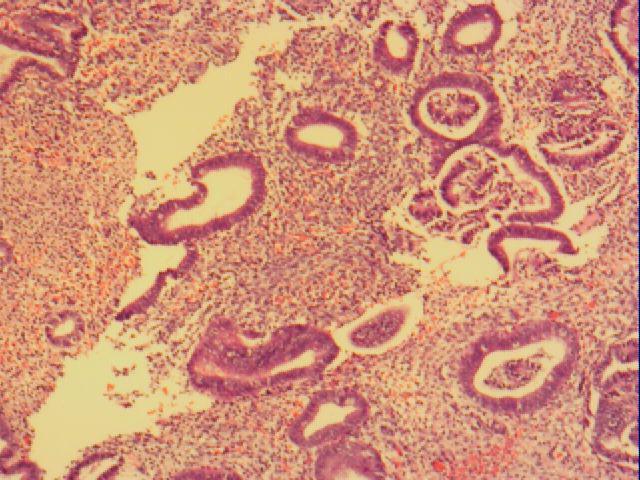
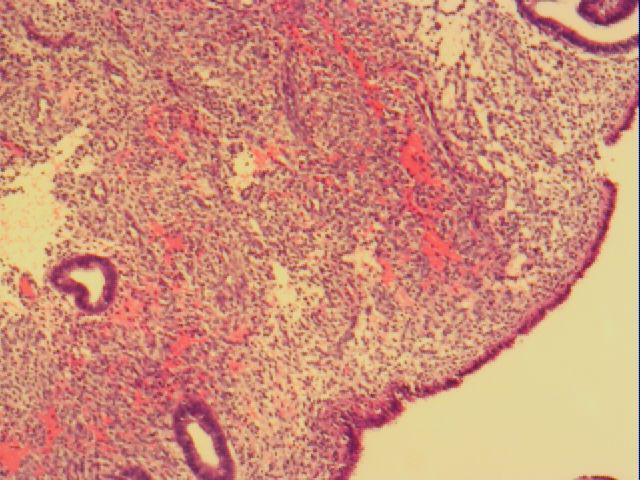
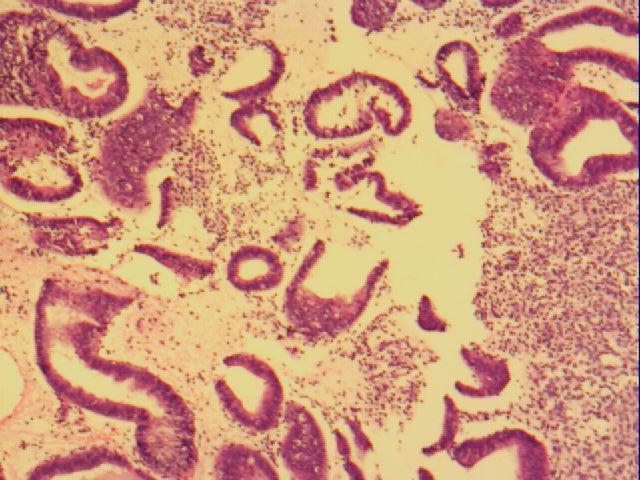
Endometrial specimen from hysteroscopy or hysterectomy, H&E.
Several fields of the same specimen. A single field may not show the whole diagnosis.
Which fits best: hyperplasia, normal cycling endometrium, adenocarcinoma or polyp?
Polyp.